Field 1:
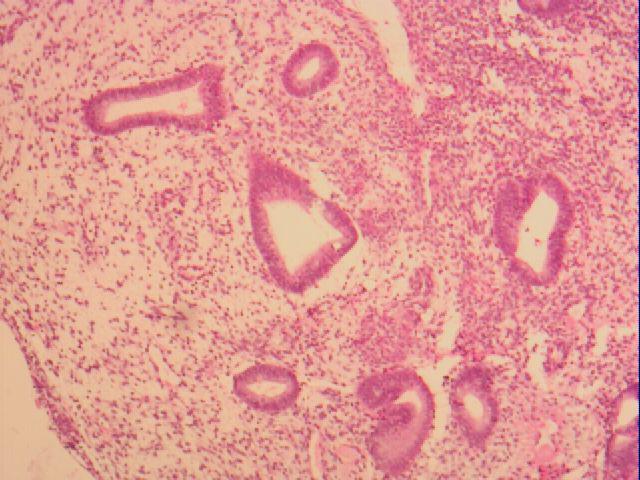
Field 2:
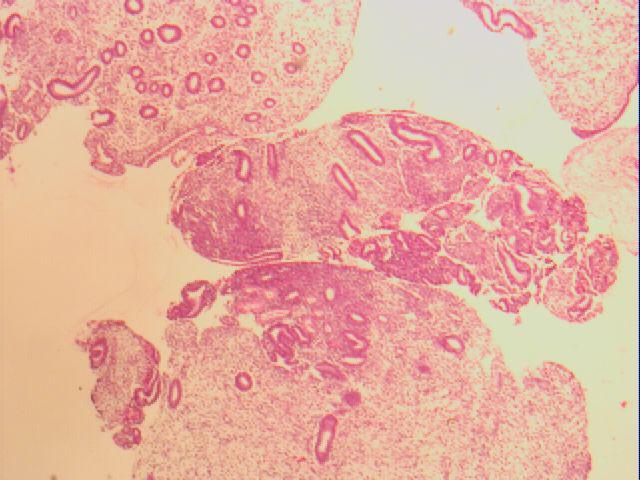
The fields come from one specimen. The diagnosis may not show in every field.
H&E section of the uterine lining.
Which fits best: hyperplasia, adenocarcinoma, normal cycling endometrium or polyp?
Normal cycling endometrium.
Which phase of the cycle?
Proliferative.